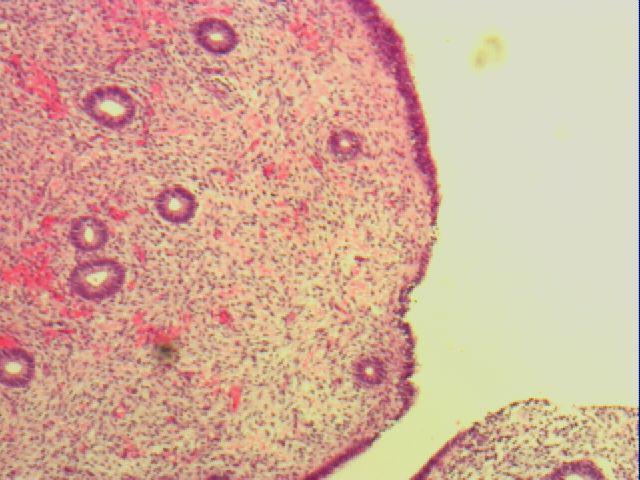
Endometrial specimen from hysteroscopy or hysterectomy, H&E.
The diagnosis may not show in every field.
The findings are those of proliferative-phase endometrium.